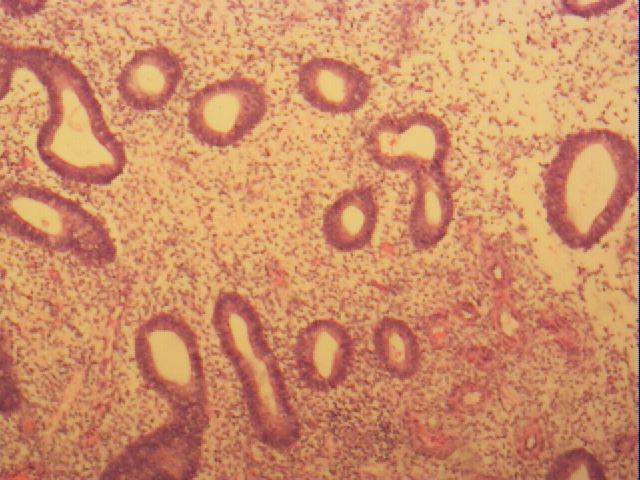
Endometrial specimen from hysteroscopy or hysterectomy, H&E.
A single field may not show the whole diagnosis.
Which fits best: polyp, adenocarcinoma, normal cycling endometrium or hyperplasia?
Normal cycling endometrium.
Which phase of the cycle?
Proliferative.